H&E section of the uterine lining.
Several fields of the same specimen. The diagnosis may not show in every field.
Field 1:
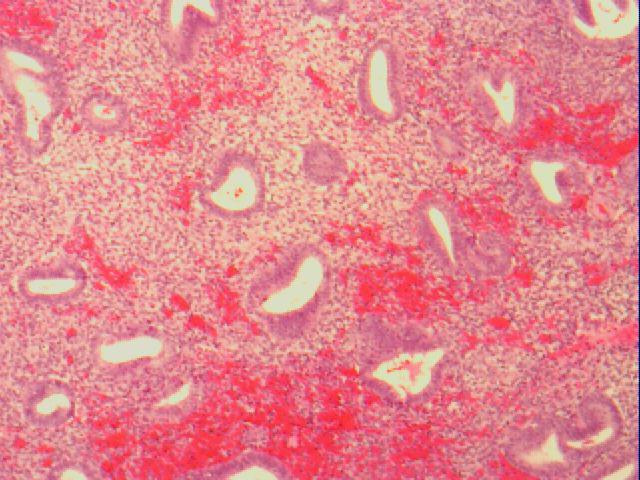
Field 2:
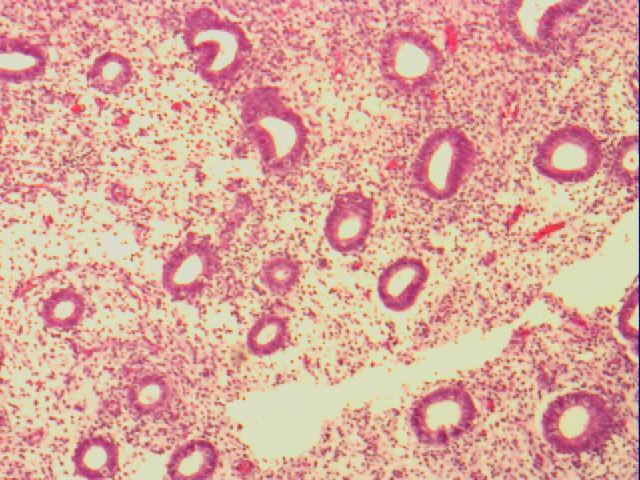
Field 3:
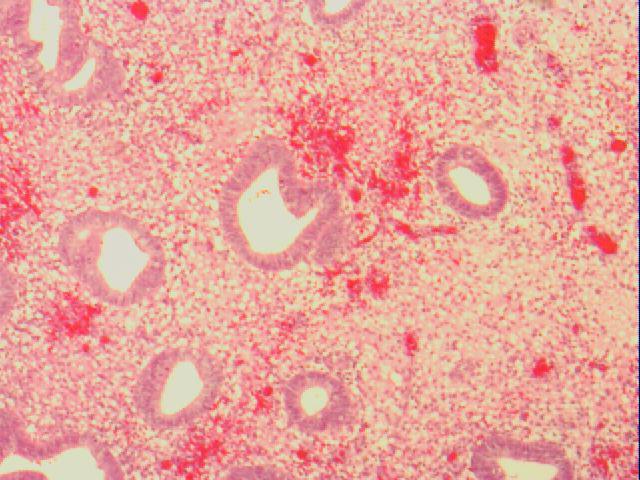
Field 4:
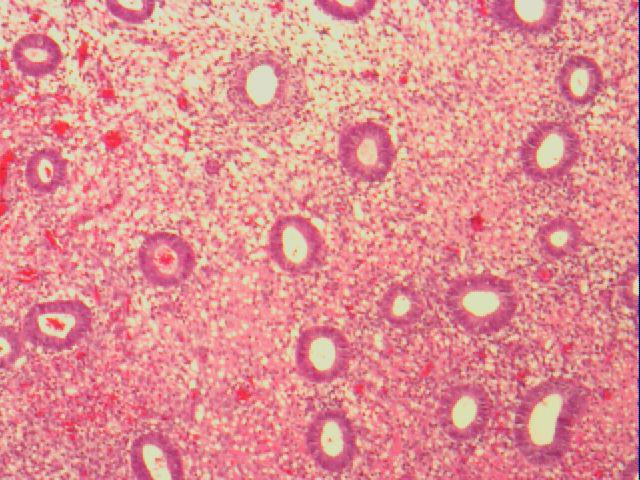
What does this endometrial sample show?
Proliferative-phase endometrium.